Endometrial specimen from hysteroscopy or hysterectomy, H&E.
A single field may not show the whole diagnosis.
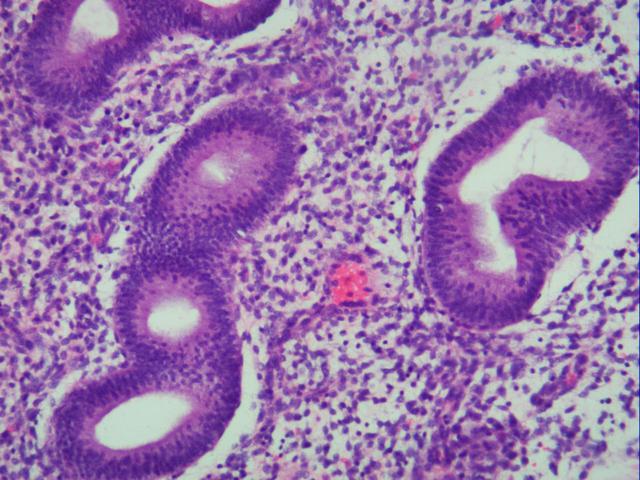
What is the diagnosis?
Normal proliferative endometrium.